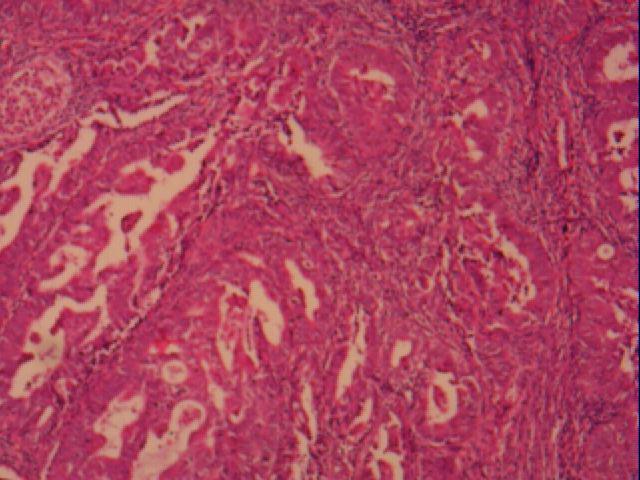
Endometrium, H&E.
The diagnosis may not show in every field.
Diagnosis: endometrial adenocarcinoma.